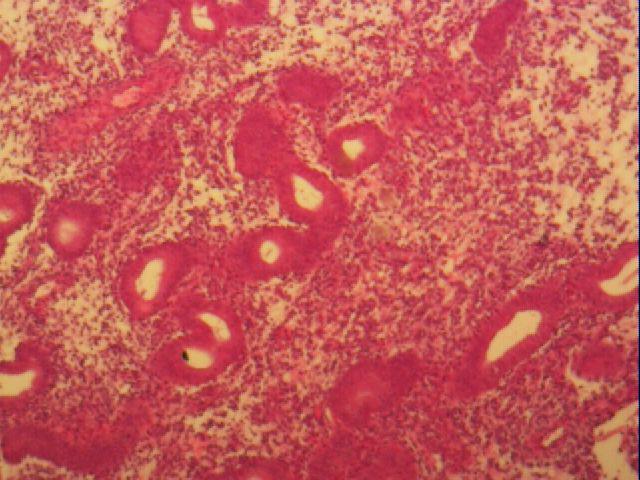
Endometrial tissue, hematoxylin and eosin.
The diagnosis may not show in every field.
The findings are those of normal endometrium, proliferative (follicular) phase.